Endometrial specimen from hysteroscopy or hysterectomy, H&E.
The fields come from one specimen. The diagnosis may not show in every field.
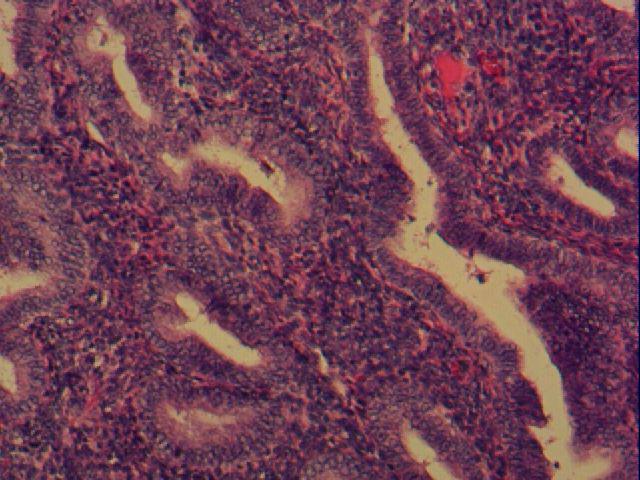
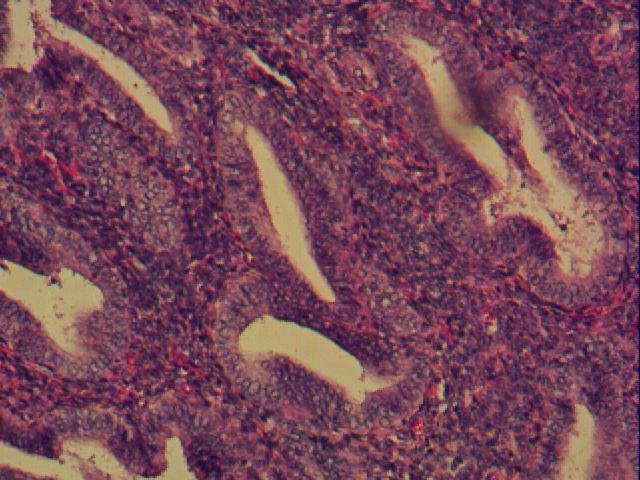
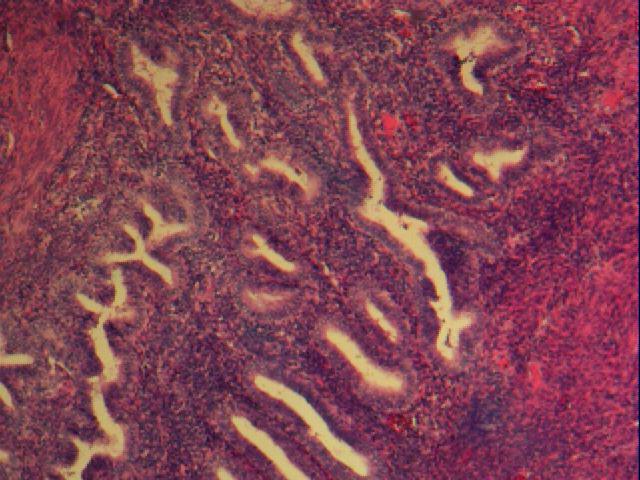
Appearances are of normal endometrium, proliferative (follicular) phase.